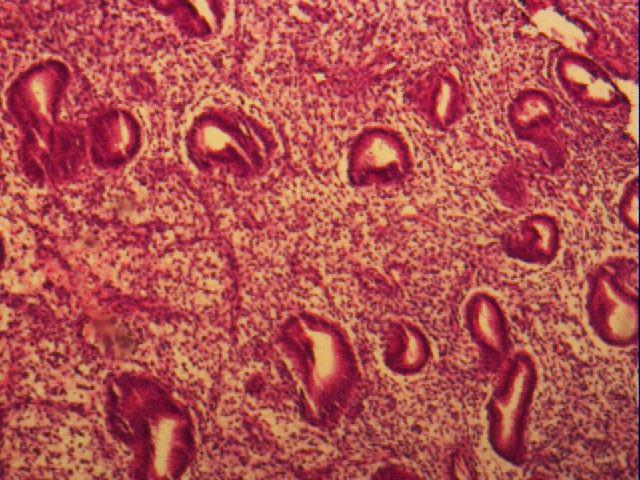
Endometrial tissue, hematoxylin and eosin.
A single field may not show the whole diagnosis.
The tissue shows normal endometrium, proliferative (follicular) phase.